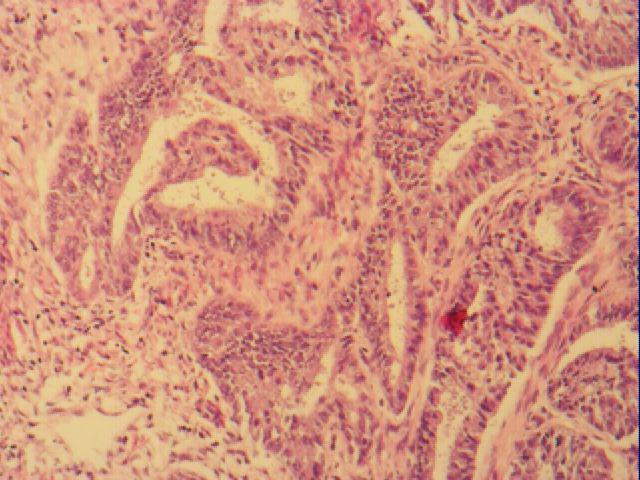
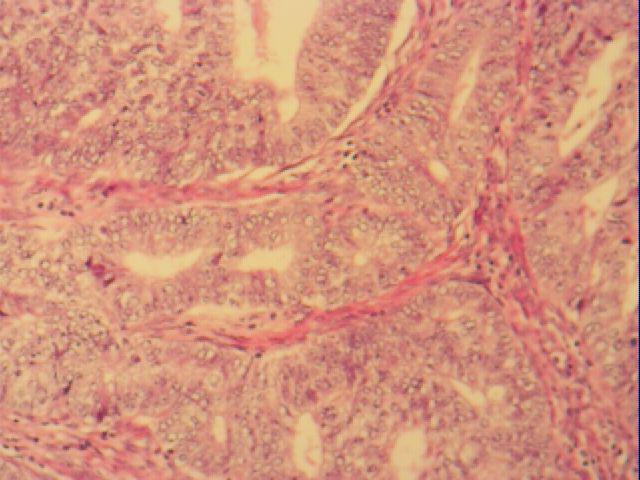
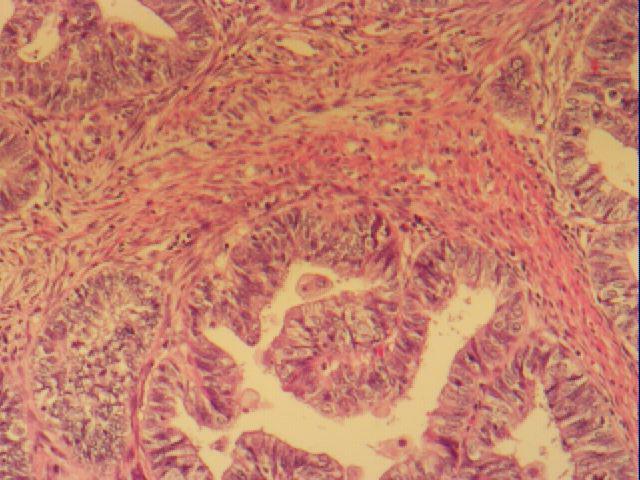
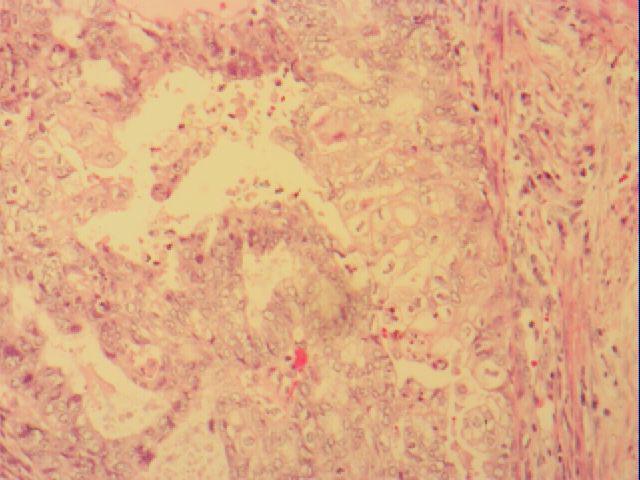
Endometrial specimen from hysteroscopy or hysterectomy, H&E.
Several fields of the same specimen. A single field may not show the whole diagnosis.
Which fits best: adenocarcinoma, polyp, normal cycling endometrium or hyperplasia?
Adenocarcinoma.